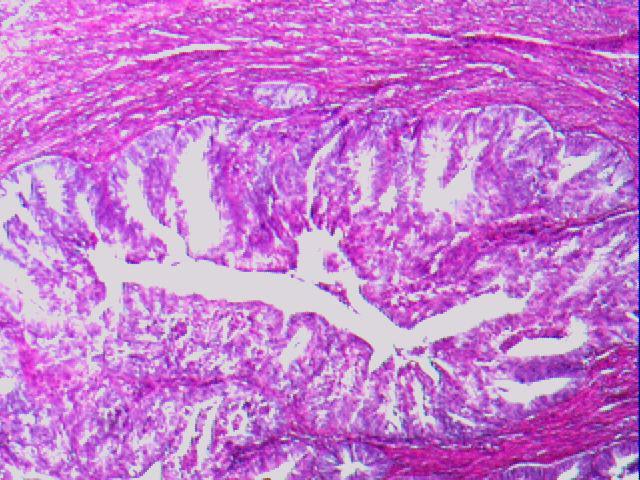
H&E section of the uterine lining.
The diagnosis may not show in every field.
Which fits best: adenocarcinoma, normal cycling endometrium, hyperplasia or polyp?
Adenocarcinoma.